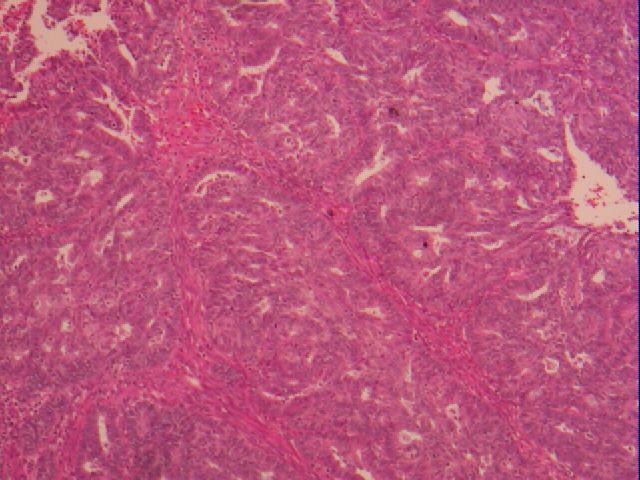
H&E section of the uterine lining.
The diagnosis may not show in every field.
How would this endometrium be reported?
Endometrial adenocarcinoma.